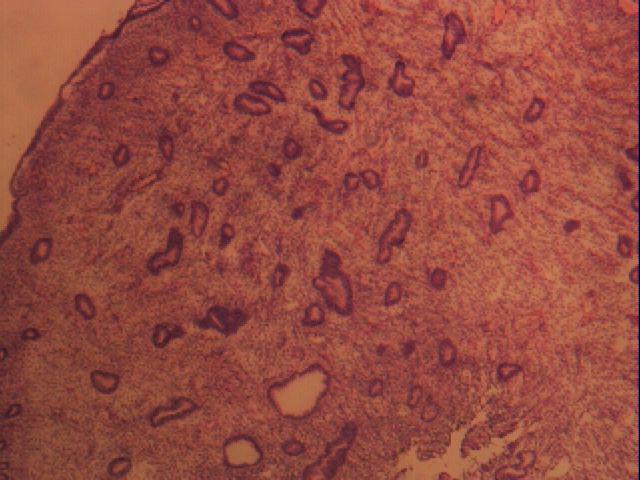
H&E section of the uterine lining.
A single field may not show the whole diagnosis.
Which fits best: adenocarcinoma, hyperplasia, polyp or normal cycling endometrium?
Polyp.